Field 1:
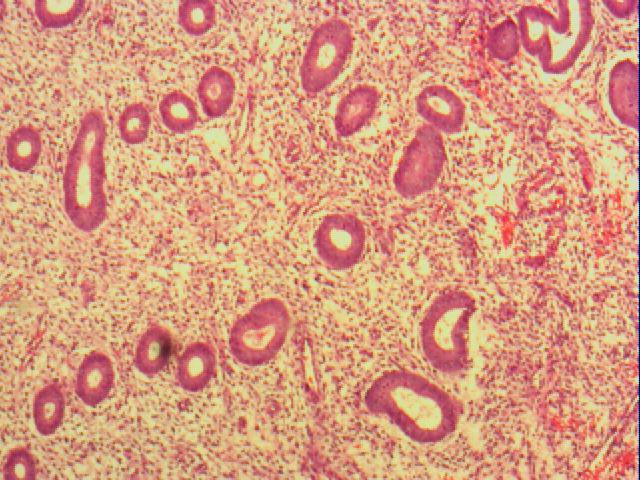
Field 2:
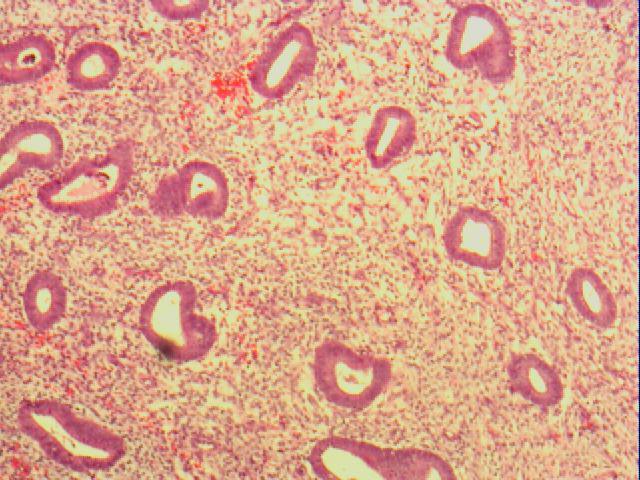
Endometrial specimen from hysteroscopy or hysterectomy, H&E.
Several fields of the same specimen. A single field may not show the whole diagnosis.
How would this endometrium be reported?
Benign endometrial polyp.